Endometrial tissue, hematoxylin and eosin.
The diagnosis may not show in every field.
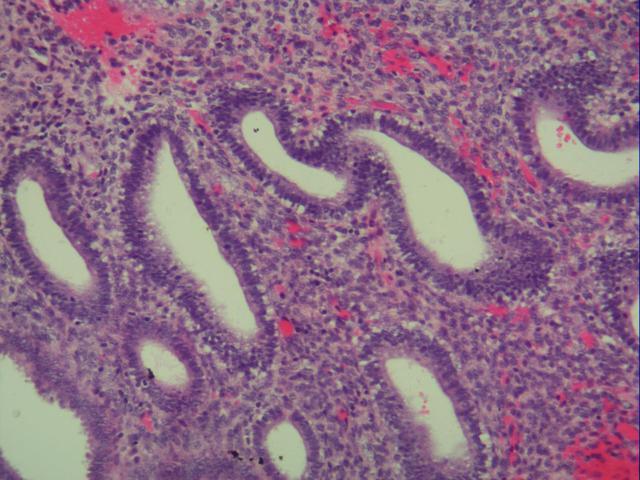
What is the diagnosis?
Normal endometrium, secretory (luteal) phase.